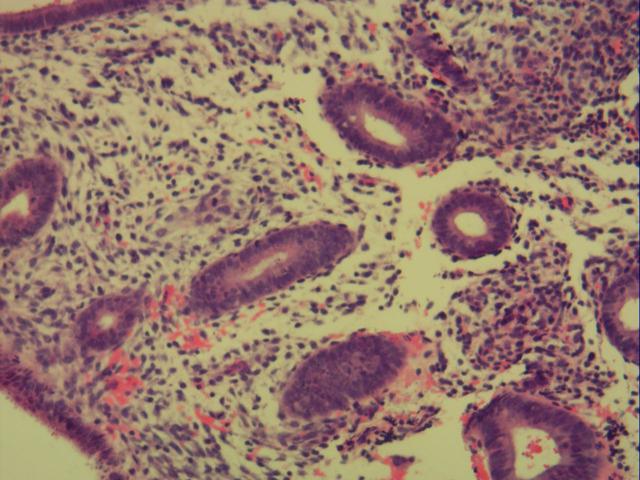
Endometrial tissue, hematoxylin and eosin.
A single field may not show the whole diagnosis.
The tissue shows proliferative-phase endometrium.